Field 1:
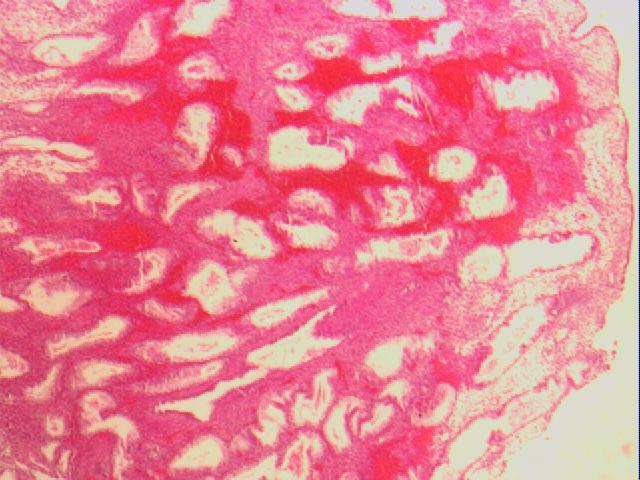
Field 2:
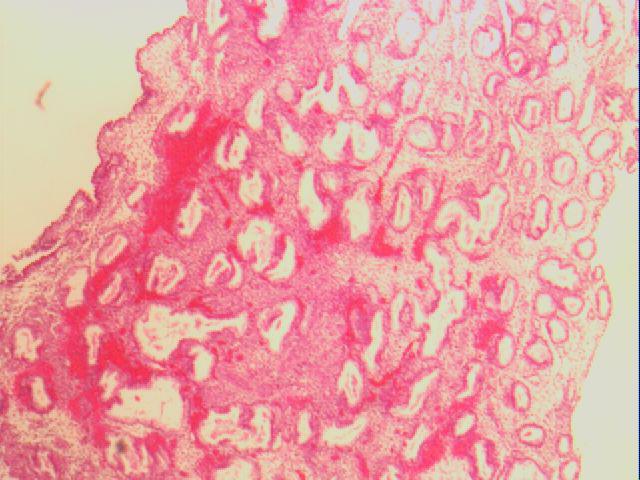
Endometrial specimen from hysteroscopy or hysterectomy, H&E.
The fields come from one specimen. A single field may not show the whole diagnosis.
Appearances are of normal secretory endometrium.